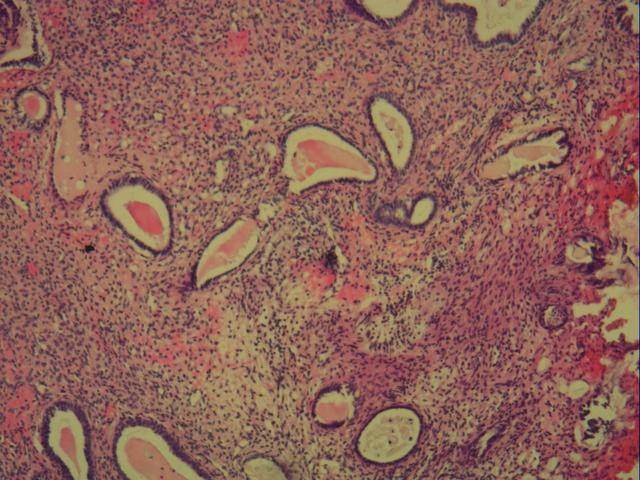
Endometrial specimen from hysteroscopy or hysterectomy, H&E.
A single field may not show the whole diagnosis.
Appearances are of an endometrial polyp.